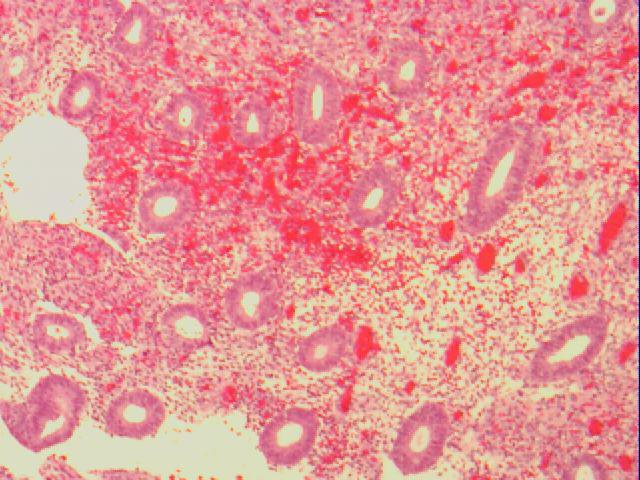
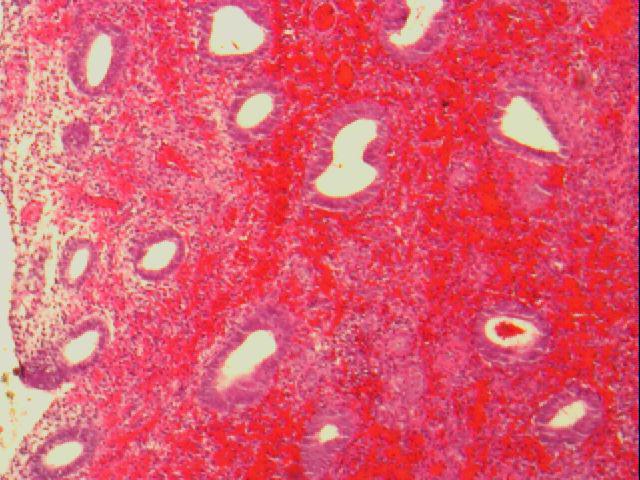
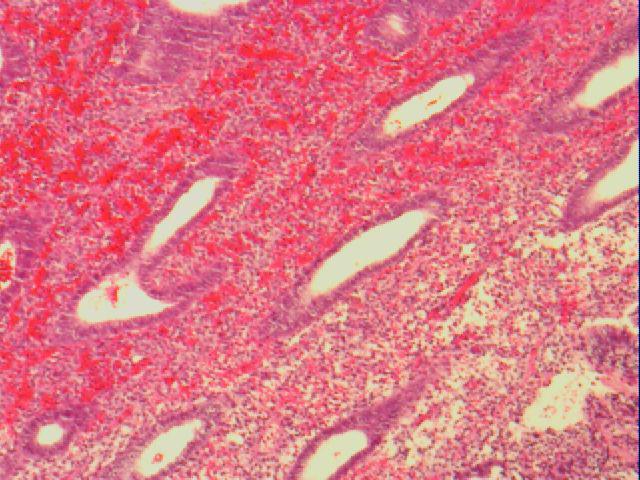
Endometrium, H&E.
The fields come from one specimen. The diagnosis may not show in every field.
Impression: proliferative-phase endometrium.